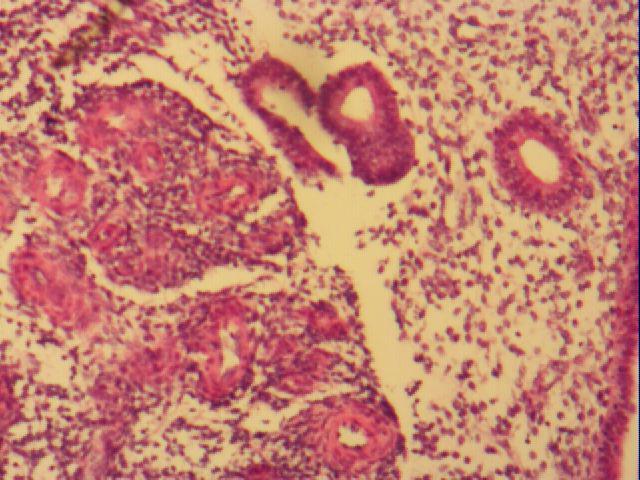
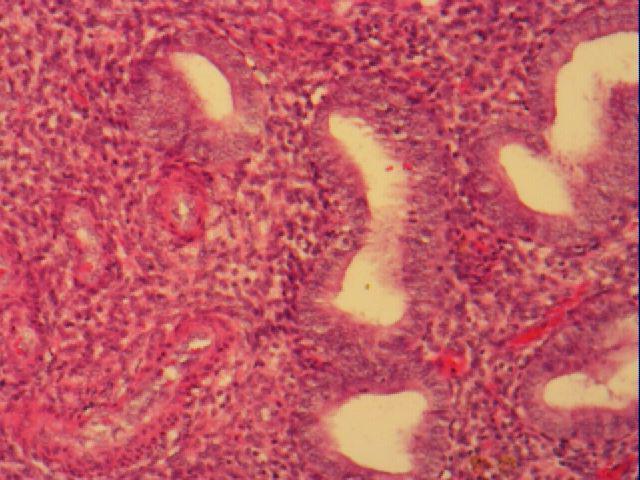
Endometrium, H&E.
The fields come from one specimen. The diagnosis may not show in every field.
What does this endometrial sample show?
Benign endometrial polyp.